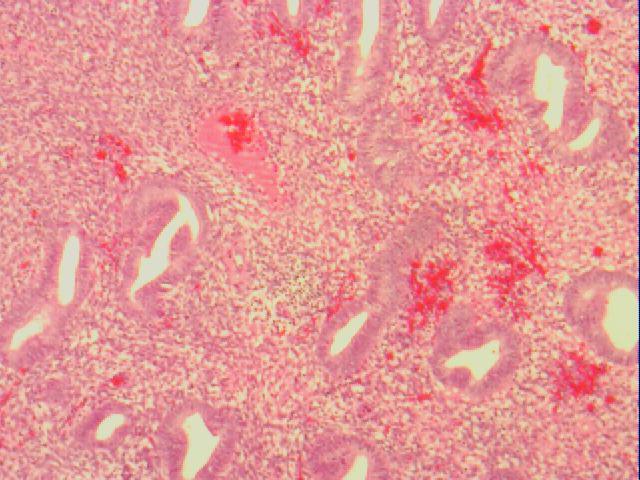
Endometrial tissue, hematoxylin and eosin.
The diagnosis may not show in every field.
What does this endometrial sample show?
Benign endometrial polyp.